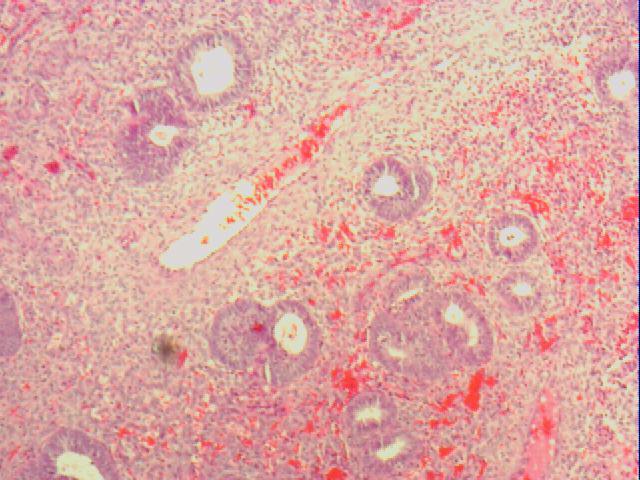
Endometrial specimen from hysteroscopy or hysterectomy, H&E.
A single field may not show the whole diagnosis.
Appearances are of proliferative-phase endometrium.